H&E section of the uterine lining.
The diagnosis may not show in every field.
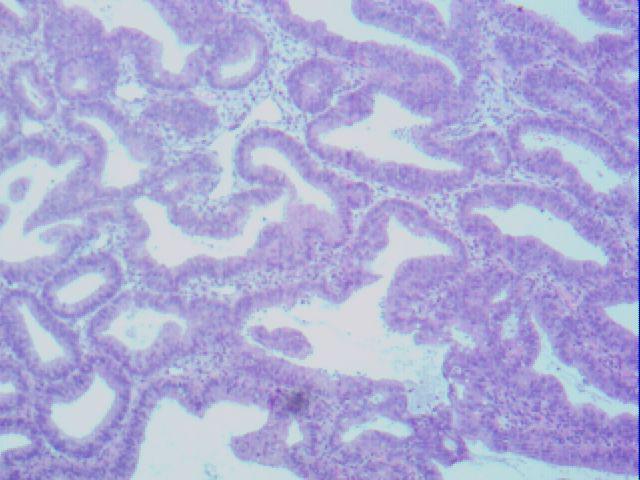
The findings are those of endometrial hyperplasia, complex pattern.